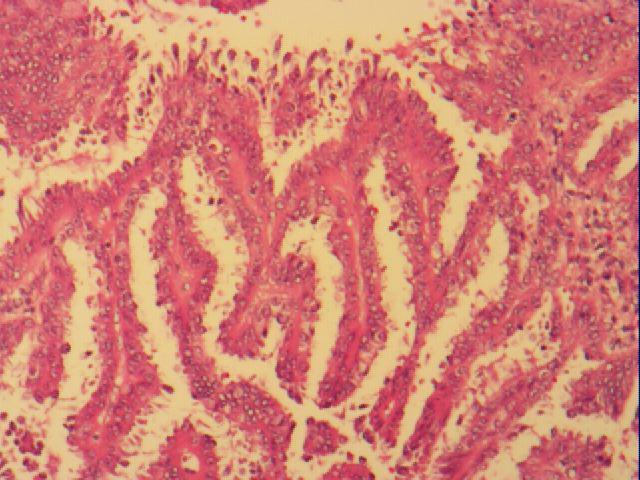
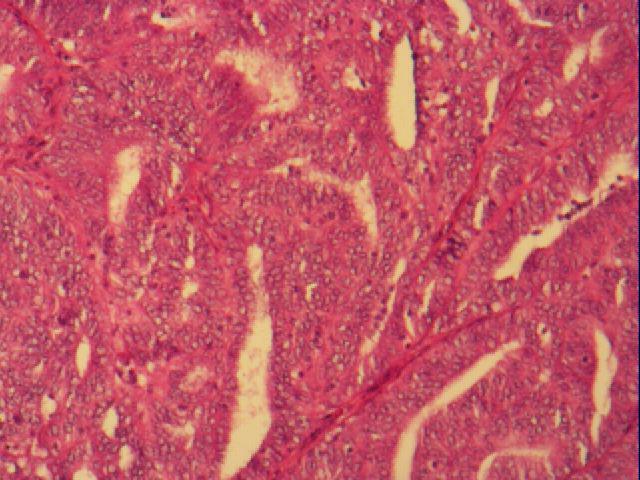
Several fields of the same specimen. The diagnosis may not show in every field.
Endometrial specimen from hysteroscopy or hysterectomy, H&E.
Diagnosis: adenocarcinoma of the endometrium.